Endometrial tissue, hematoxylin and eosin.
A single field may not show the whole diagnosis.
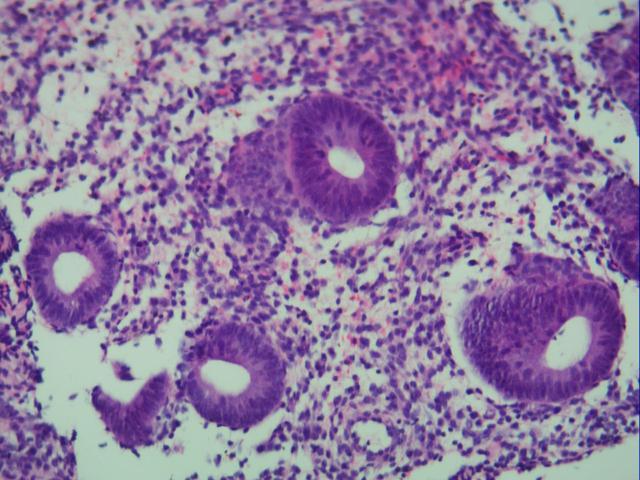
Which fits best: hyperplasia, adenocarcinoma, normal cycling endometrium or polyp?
Normal cycling endometrium.
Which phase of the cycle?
Proliferative.